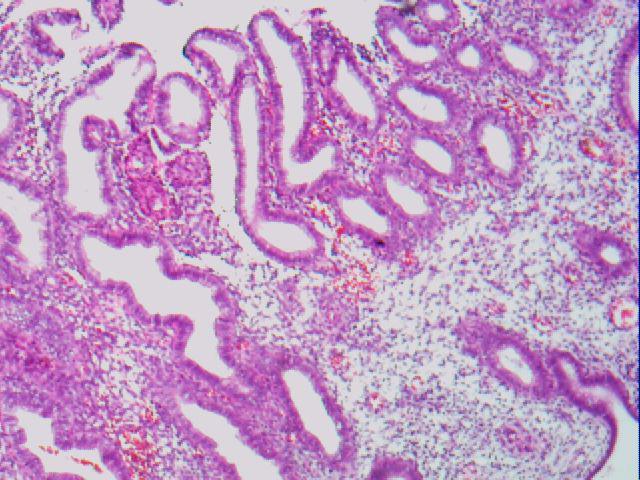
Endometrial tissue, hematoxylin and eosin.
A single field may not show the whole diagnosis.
Impression: normal secretory endometrium.